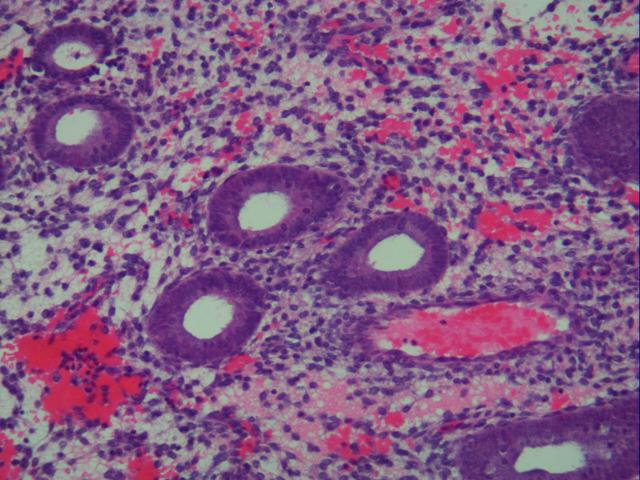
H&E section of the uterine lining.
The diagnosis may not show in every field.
The findings are those of normal proliferative endometrium.